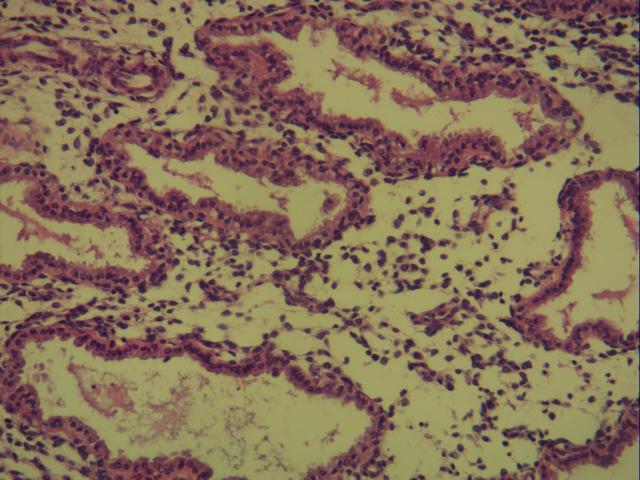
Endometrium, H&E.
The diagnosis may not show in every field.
The findings are those of secretory-phase endometrium.